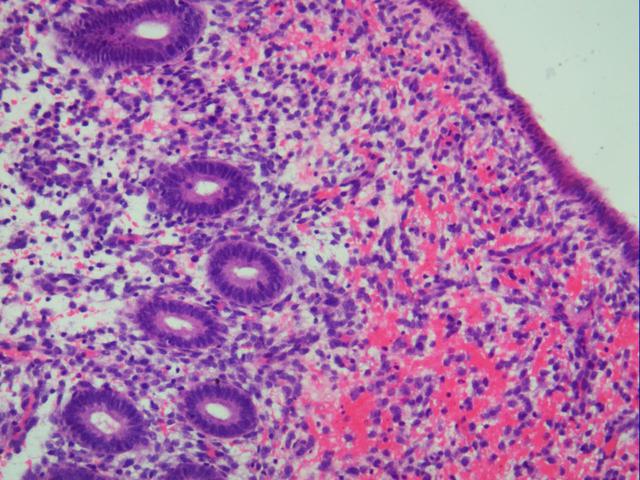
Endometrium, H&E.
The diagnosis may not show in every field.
Diagnosis: proliferative-phase endometrium.